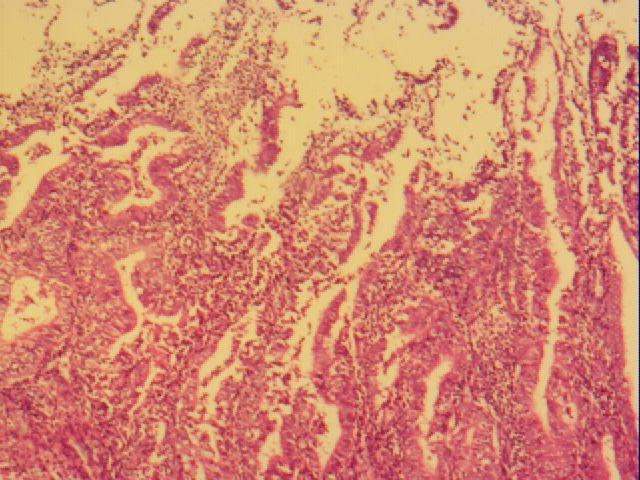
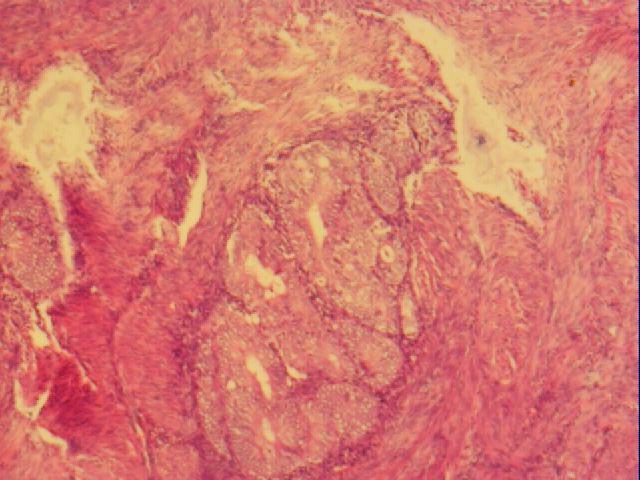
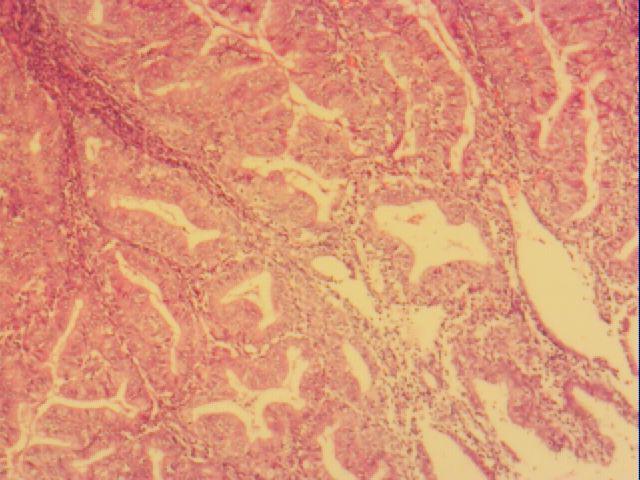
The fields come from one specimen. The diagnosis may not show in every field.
Endometrial tissue, hematoxylin and eosin.
The tissue shows adenocarcinoma of the endometrium.